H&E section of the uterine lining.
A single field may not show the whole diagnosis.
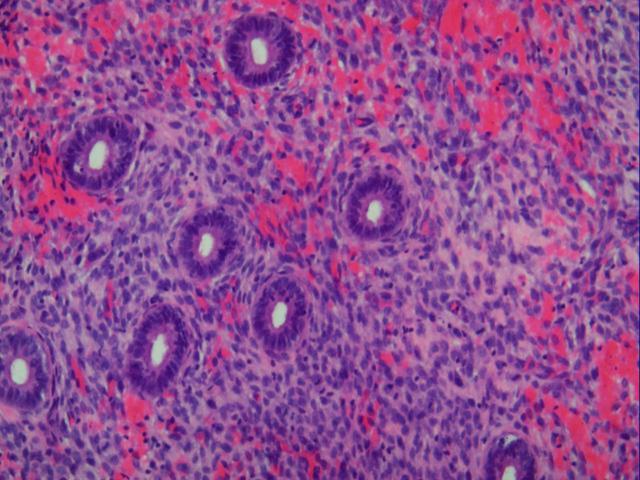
Diagnosis: normal proliferative endometrium.